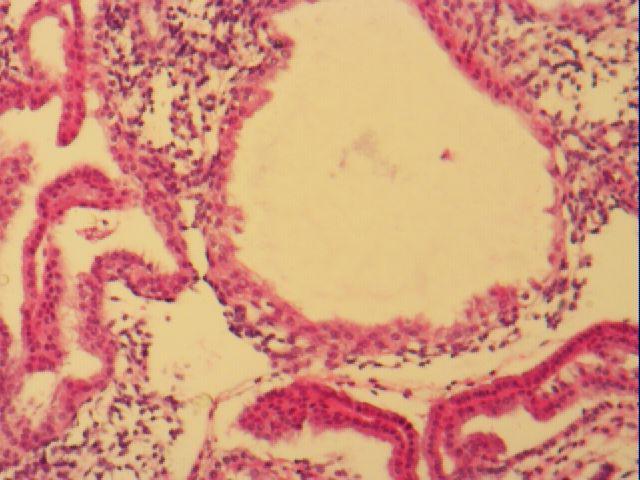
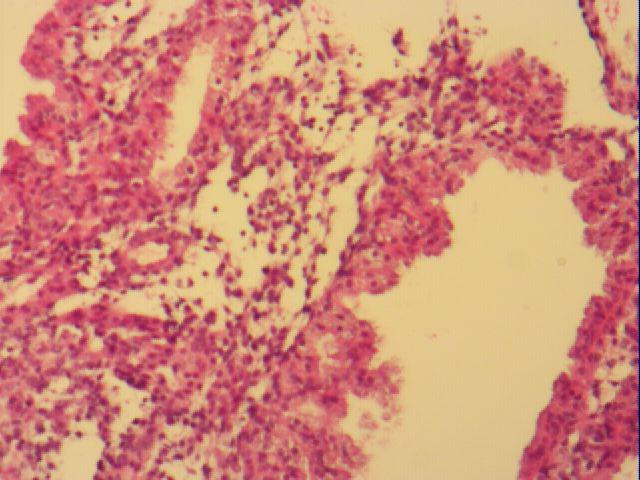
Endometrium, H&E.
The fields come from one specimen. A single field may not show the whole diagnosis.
Diagnosis: normal secretory endometrium.